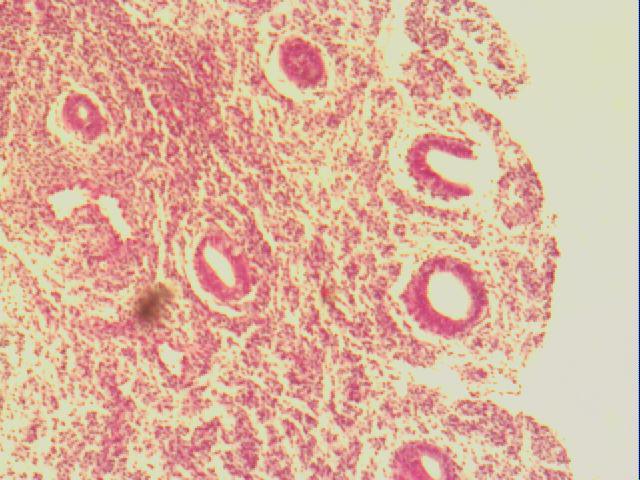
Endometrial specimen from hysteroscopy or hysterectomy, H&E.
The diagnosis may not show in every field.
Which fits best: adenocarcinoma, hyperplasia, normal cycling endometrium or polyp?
Normal cycling endometrium.
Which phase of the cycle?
Proliferative.